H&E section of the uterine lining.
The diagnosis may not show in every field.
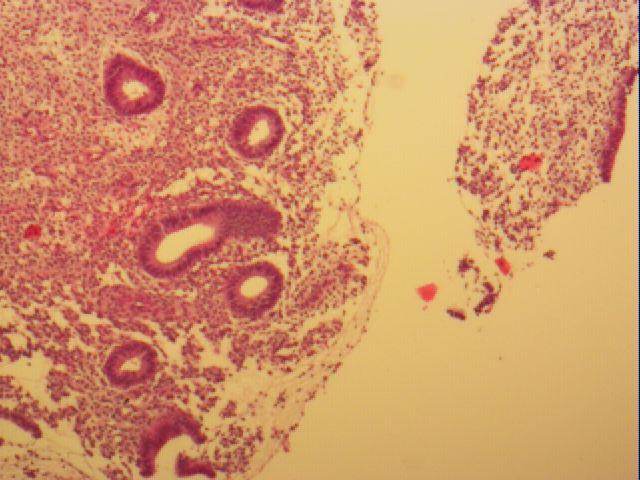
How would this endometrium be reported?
Normal proliferative endometrium.